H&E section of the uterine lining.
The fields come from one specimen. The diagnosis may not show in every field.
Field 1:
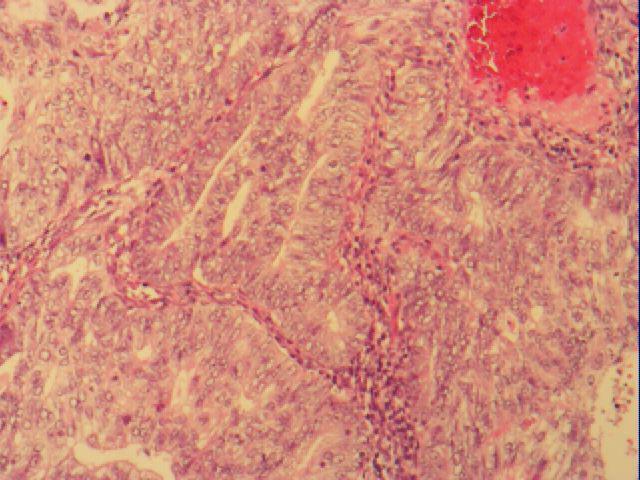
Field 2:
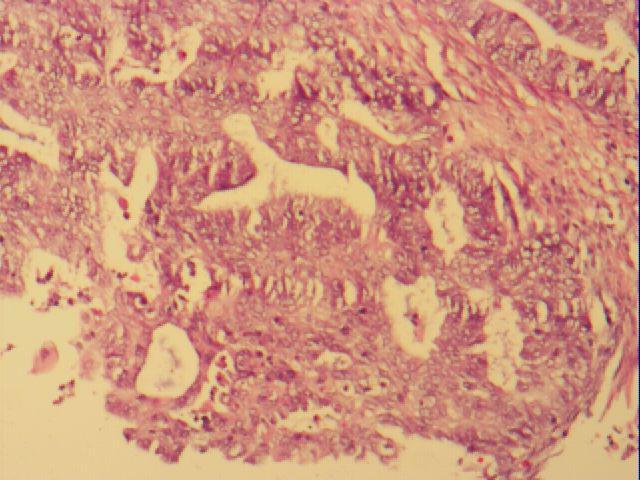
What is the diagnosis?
Endometrial adenocarcinoma.